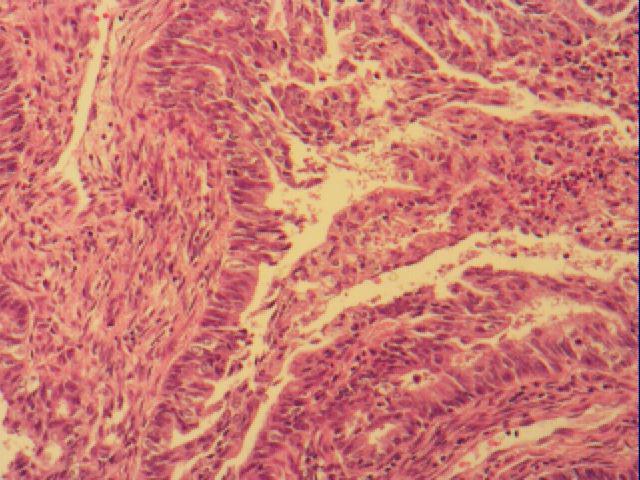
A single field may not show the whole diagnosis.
Endometrium, H&E.
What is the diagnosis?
Adenocarcinoma of the endometrium.